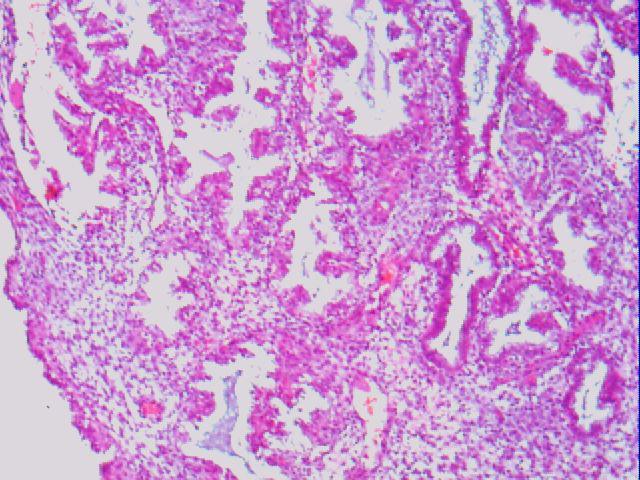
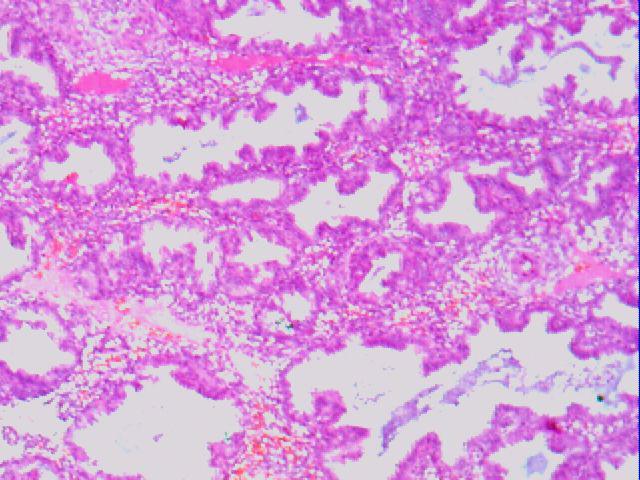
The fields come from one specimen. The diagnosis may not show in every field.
Endometrium, H&E.
Diagnosis: normal secretory endometrium.